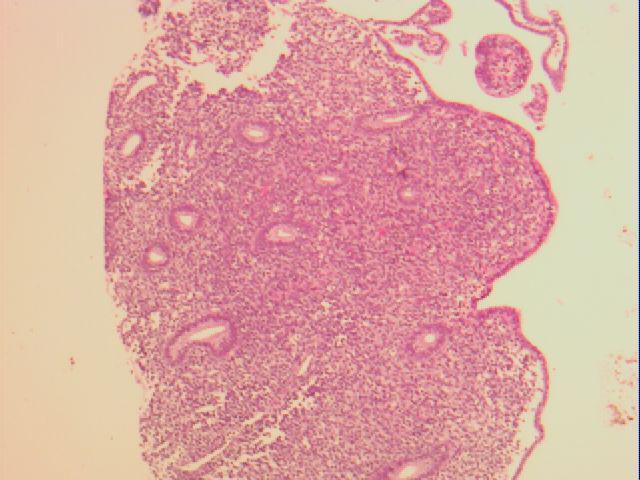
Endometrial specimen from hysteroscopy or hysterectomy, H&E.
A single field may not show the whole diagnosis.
The tissue shows normal proliferative endometrium.